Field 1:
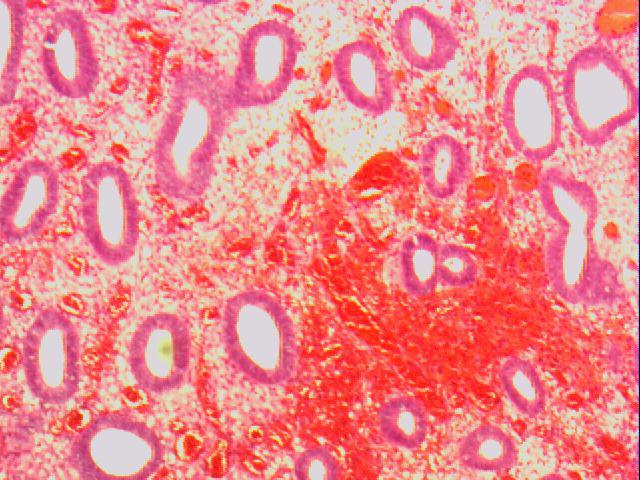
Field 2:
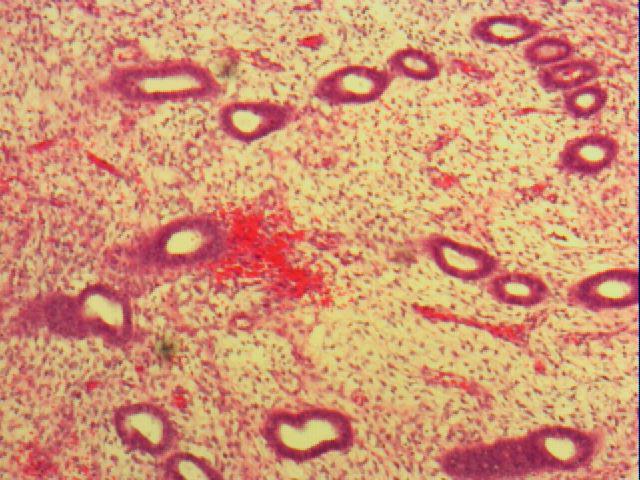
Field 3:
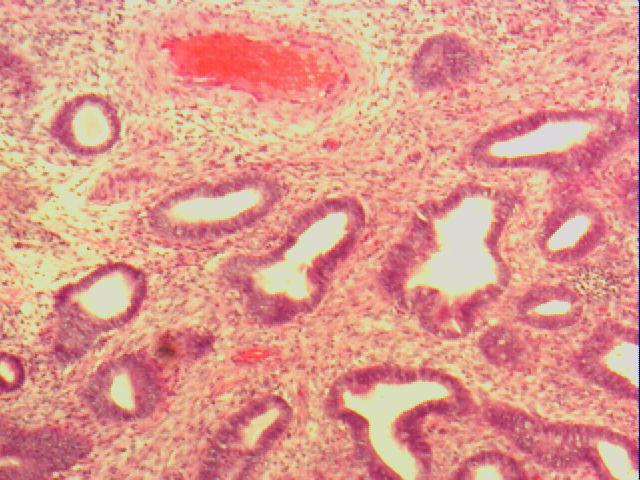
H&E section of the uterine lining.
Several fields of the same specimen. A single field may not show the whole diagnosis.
The findings are those of a benign endometrial polyp.